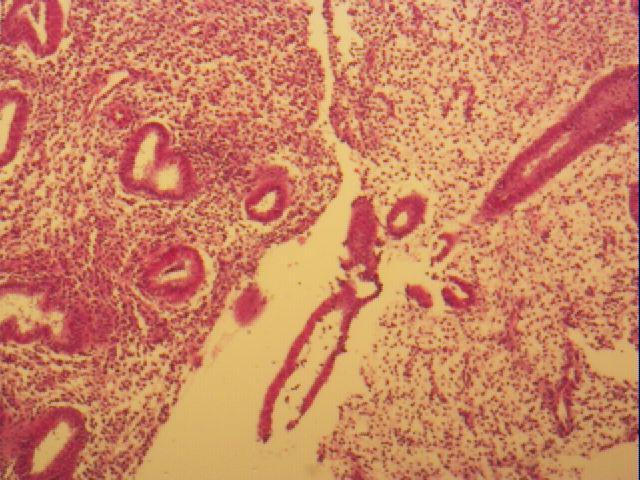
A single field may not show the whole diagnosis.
Endometrial tissue, hematoxylin and eosin.
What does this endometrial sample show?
Normal endometrium, proliferative (follicular) phase.